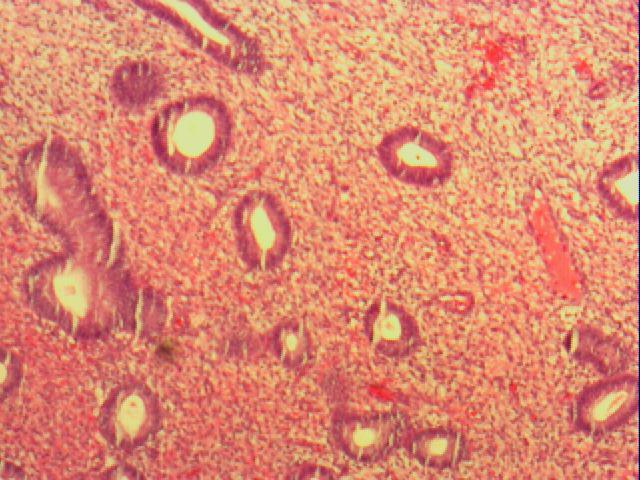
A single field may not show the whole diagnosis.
Endometrium, H&E.
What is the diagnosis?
Normal proliferative endometrium.